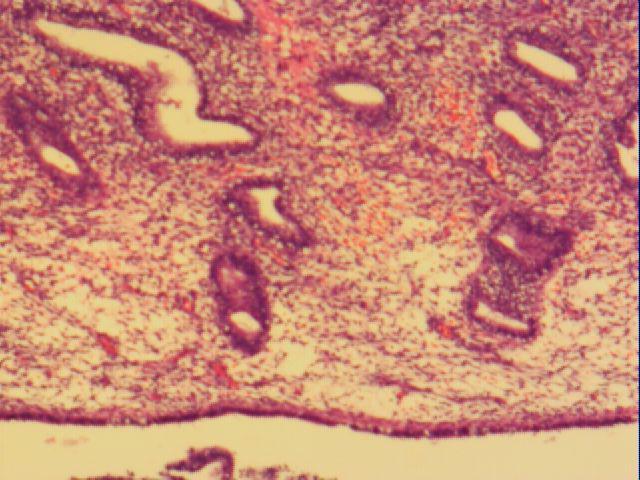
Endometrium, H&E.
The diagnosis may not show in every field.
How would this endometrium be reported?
Benign endometrial polyp.